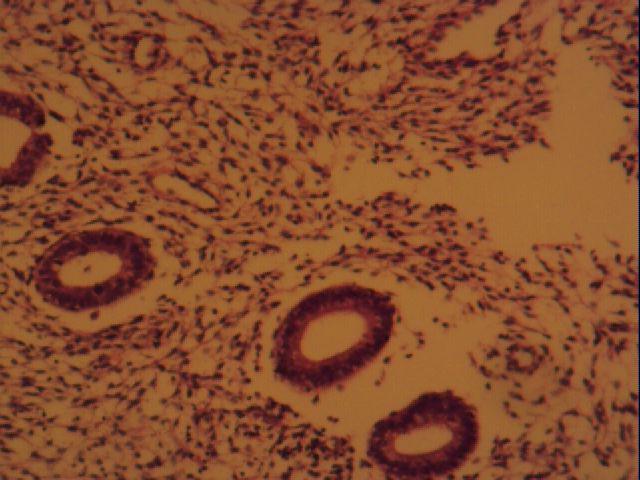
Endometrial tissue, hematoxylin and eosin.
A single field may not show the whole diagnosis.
Diagnosis: proliferative-phase endometrium.